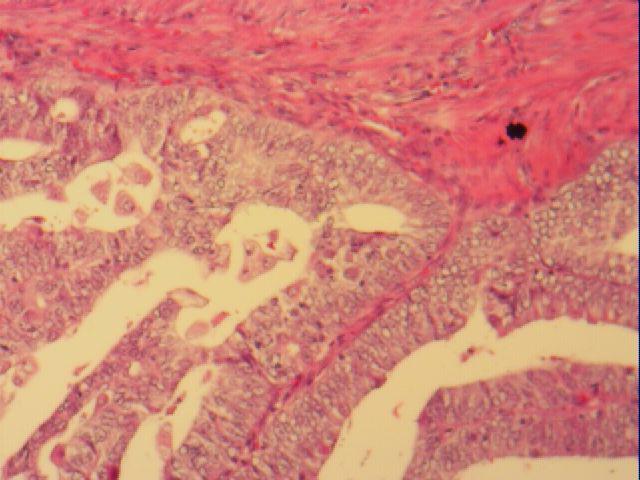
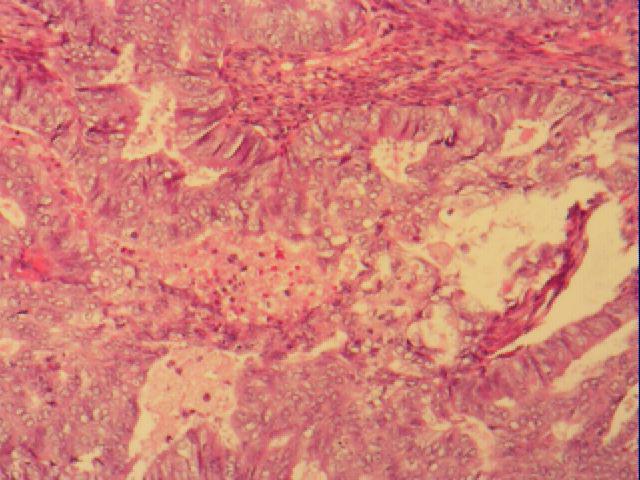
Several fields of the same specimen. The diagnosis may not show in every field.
Endometrial specimen from hysteroscopy or hysterectomy, H&E.
The tissue shows endometrial adenocarcinoma.